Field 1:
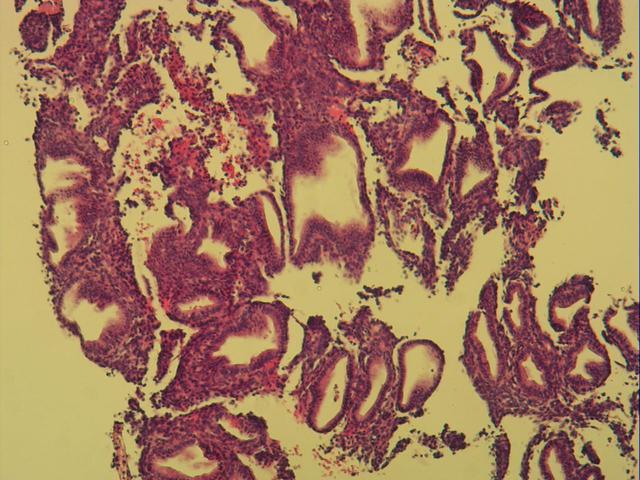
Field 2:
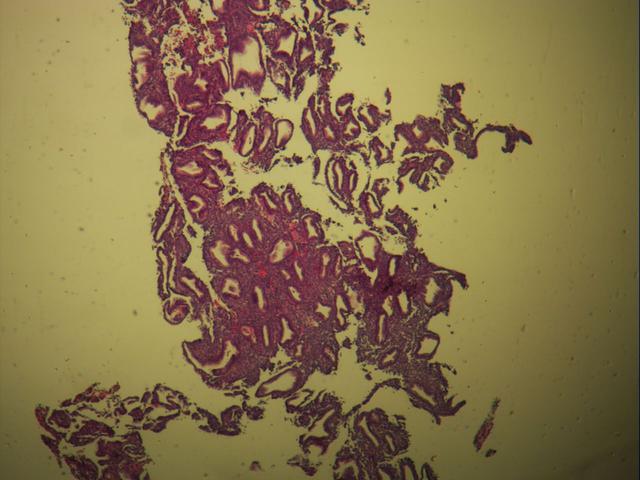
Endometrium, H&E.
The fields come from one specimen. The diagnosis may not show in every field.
The tissue shows normal endometrium, menstrual phase.